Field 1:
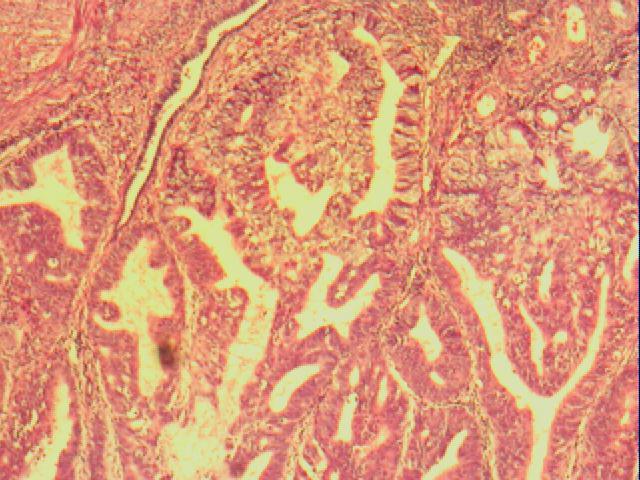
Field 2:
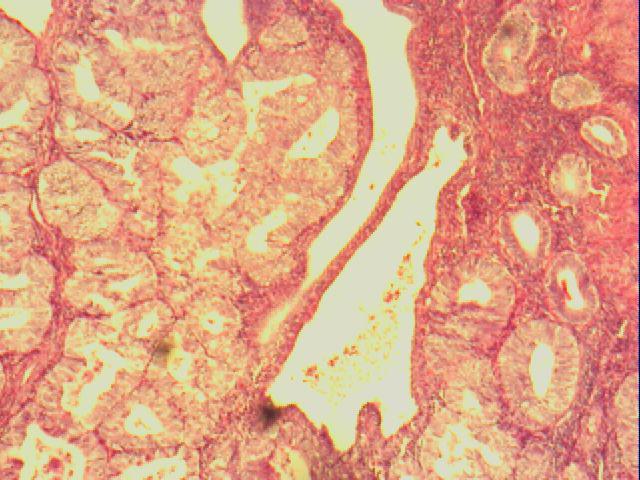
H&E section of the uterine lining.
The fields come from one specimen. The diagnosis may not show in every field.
Diagnosis: endometrial adenocarcinoma.